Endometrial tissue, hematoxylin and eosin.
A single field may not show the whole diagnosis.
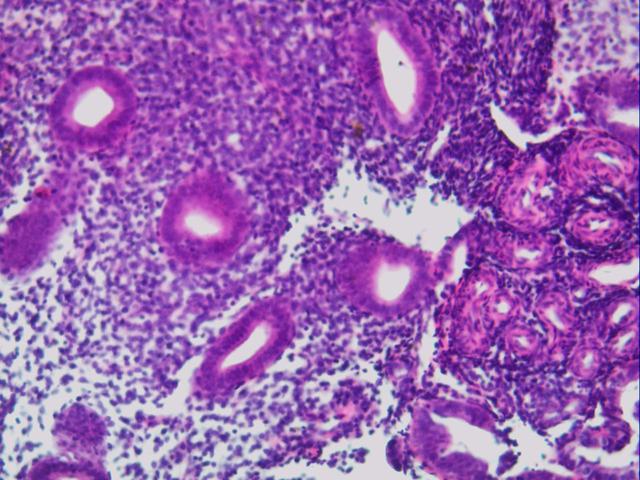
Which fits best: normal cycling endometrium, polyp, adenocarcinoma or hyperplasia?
Polyp.